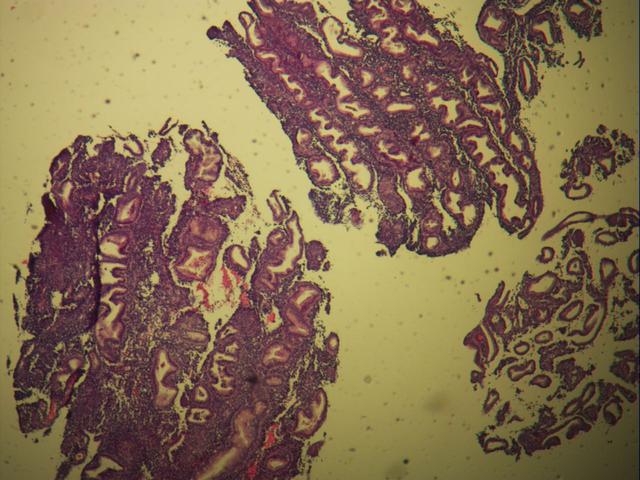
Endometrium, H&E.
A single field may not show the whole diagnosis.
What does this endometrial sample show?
Menstrual endometrium.